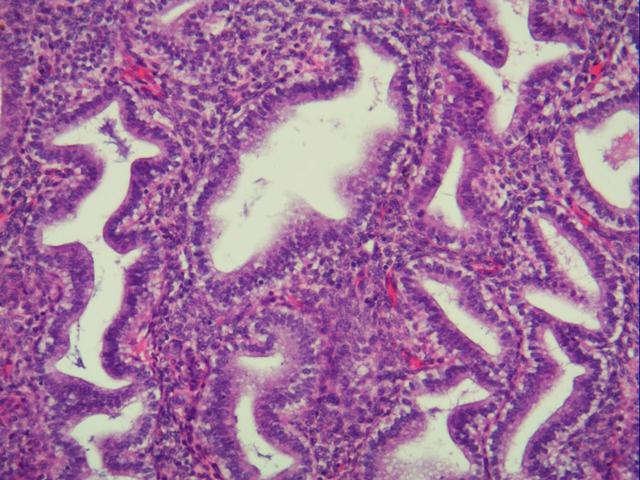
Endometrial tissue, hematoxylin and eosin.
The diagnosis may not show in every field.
Impression: normal secretory endometrium.